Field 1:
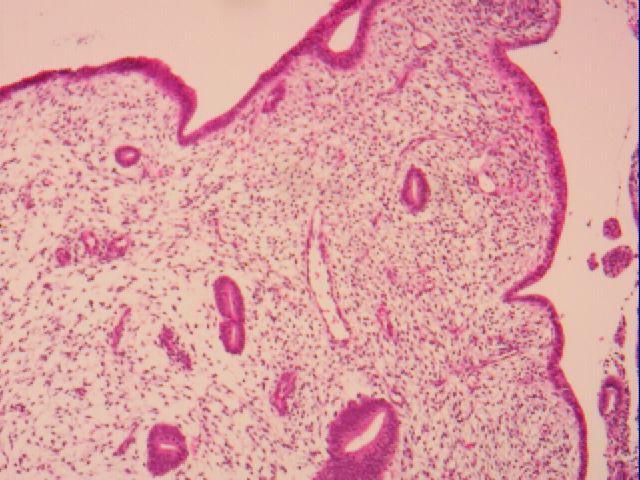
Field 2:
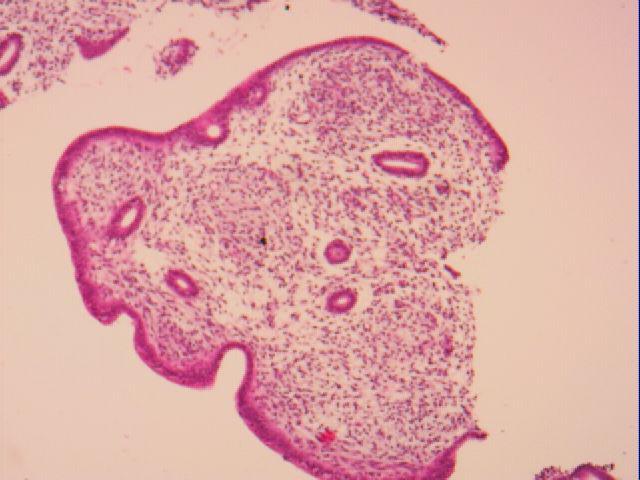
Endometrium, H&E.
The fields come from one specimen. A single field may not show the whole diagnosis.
The tissue shows a benign endometrial polyp.